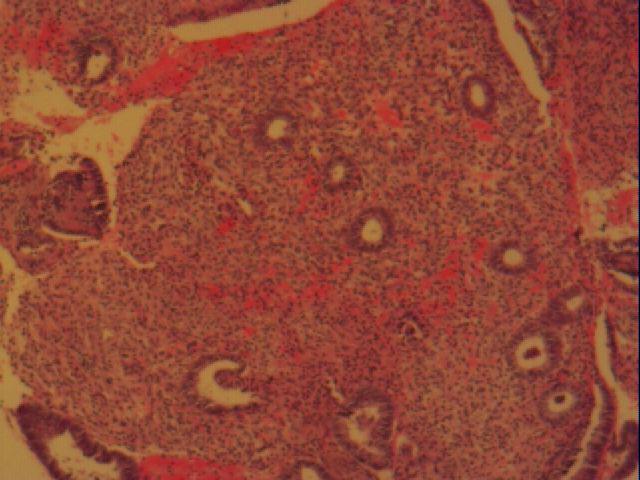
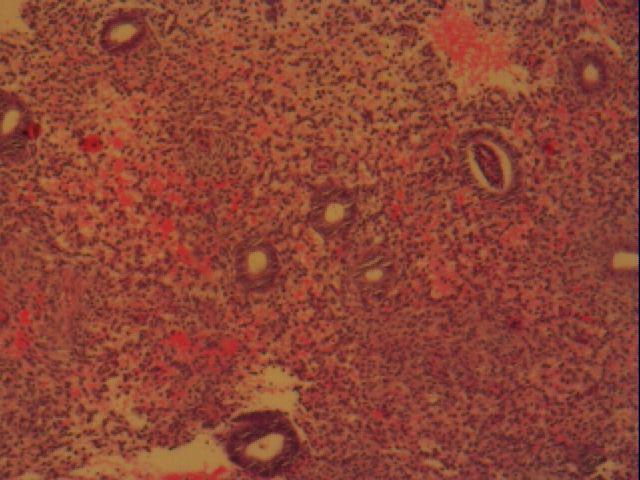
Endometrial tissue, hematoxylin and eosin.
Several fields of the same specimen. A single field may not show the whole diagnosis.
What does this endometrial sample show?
Normal endometrium, proliferative (follicular) phase.